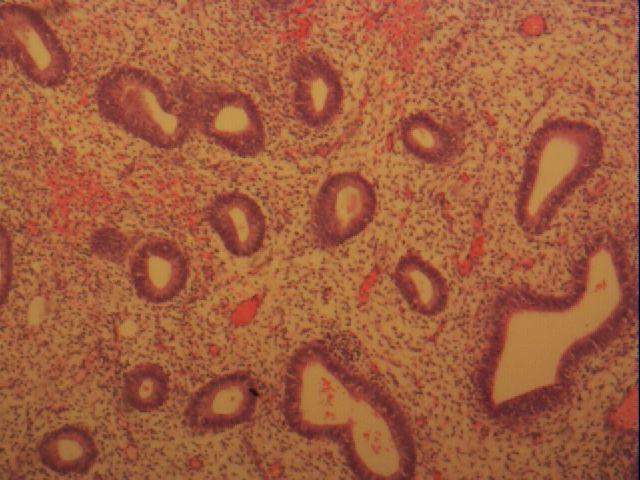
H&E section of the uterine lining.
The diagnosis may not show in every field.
The tissue shows normal endometrium, proliferative (follicular) phase.